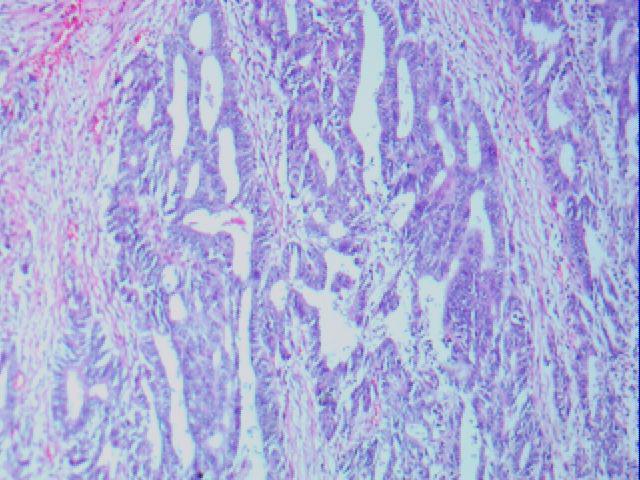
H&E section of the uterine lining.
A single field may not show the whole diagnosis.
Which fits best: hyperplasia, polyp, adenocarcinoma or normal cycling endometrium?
Adenocarcinoma.